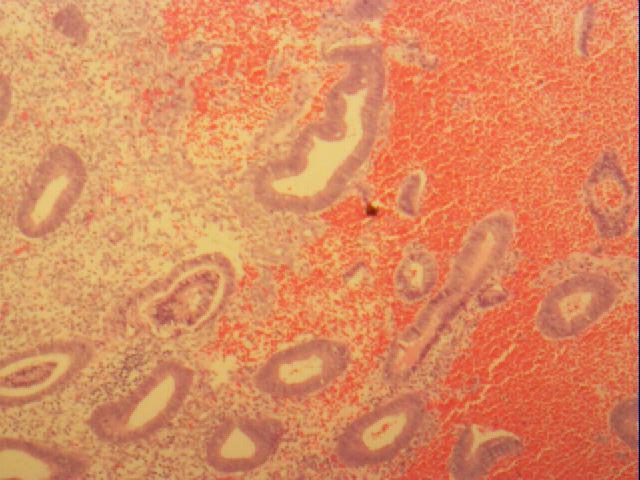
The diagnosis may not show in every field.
Endometrial specimen from hysteroscopy or hysterectomy, H&E.
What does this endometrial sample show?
Proliferative-phase endometrium.